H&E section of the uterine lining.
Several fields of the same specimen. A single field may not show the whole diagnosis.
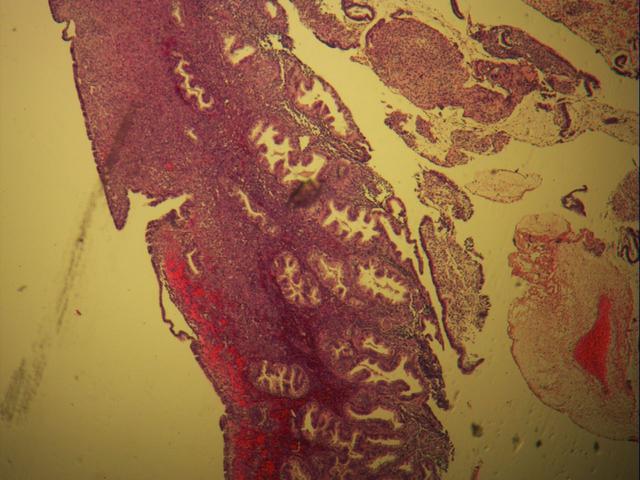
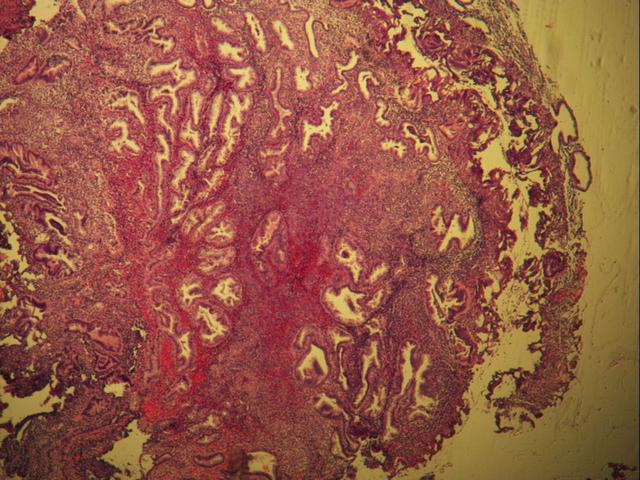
Diagnosis: normal endometrium, secretory (luteal) phase.